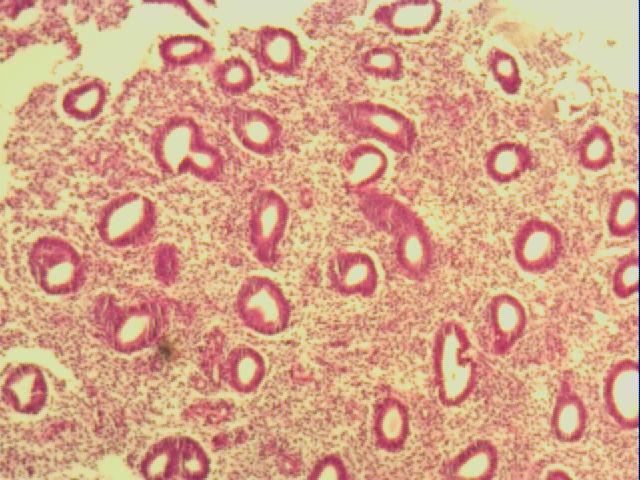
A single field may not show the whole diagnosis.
Endometrium, H&E.
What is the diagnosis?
Normal proliferative endometrium.